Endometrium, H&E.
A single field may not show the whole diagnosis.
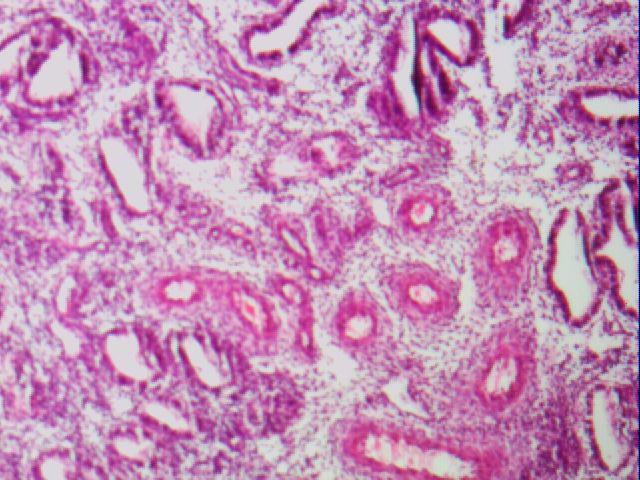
Impression: endometrial polyp.